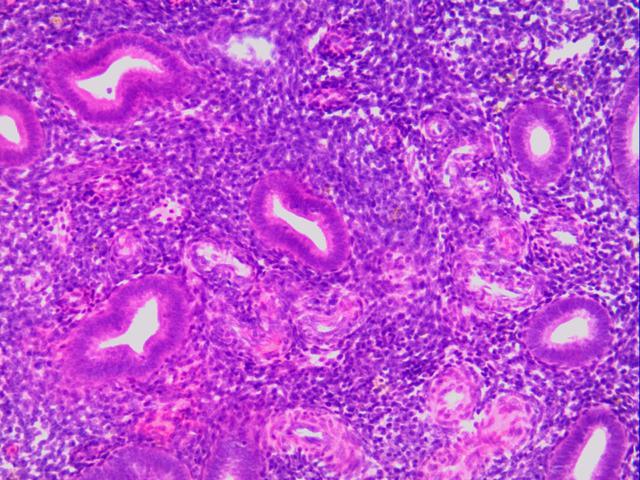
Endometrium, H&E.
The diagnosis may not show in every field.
Impression: endometrial polyp.